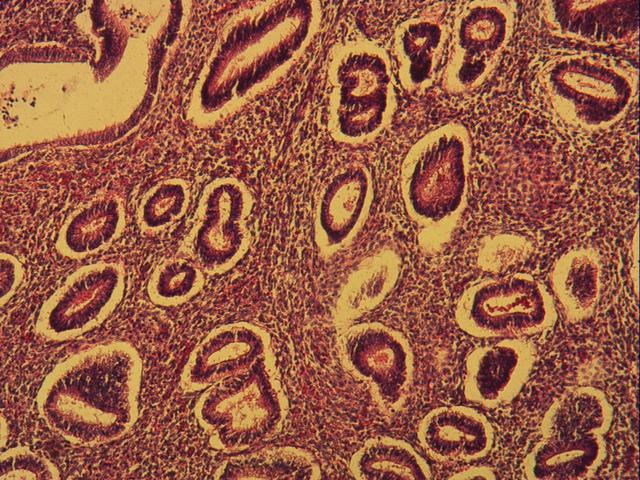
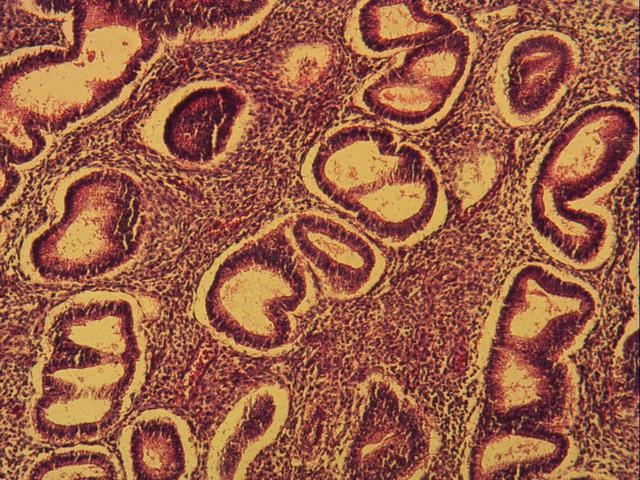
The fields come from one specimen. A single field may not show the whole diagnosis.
H&E section of the uterine lining.
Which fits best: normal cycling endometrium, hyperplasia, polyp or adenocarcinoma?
Normal cycling endometrium.
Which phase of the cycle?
Proliferative.